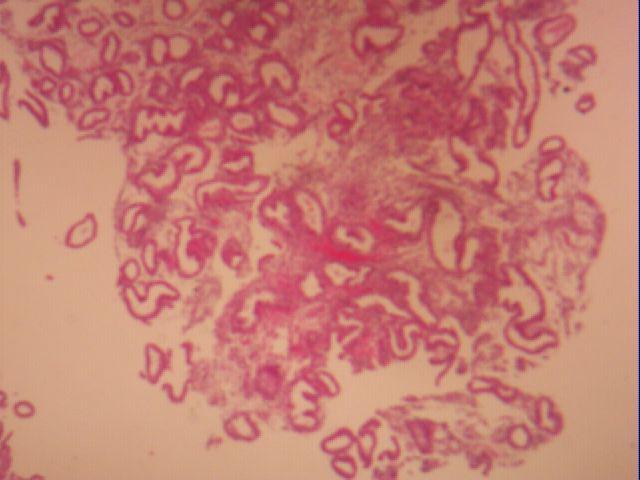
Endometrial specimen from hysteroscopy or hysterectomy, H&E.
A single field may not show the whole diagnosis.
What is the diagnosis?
Normal secretory endometrium.